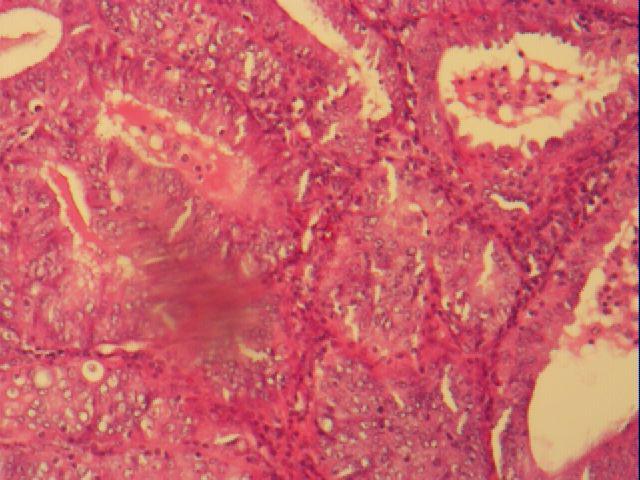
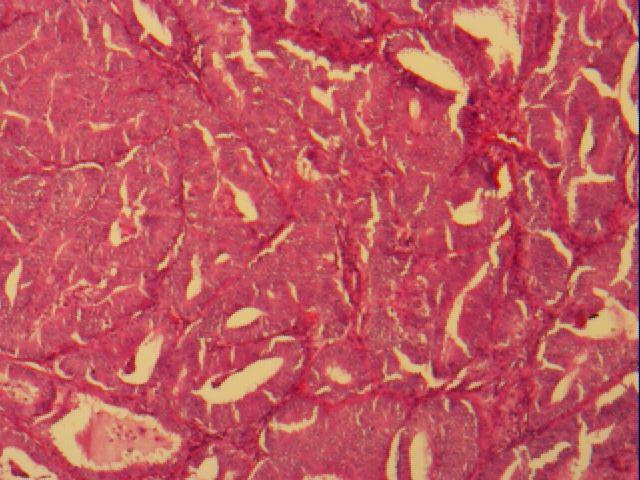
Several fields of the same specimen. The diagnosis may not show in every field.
Endometrial tissue, hematoxylin and eosin.
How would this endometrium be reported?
Endometrial adenocarcinoma.